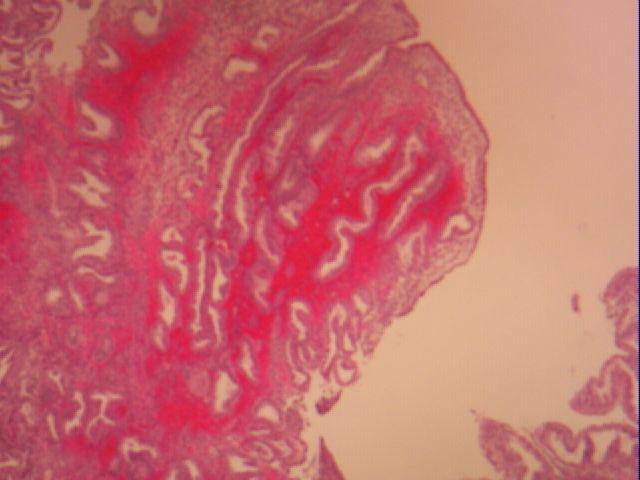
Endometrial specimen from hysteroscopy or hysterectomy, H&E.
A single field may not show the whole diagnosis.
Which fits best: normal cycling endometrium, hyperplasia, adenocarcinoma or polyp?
Normal cycling endometrium.
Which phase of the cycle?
Secretory.